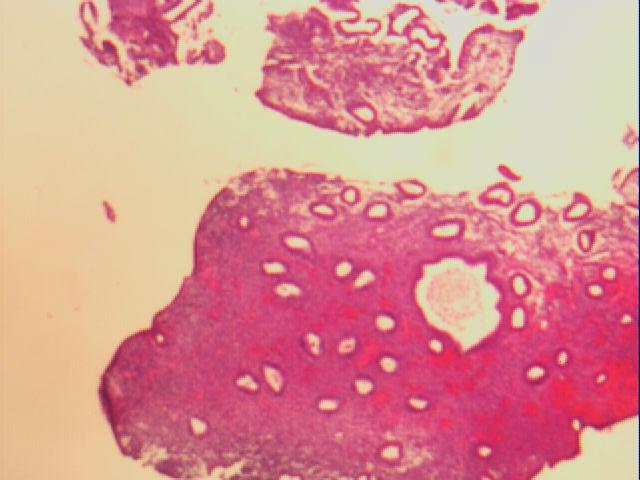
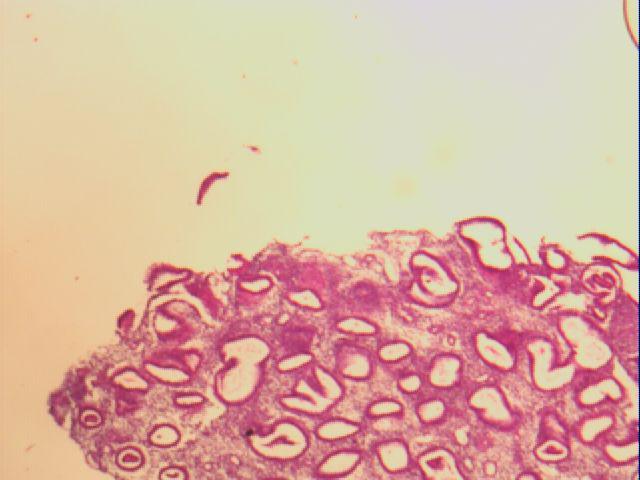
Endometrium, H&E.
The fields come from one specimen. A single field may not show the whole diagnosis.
The tissue shows normal secretory endometrium.